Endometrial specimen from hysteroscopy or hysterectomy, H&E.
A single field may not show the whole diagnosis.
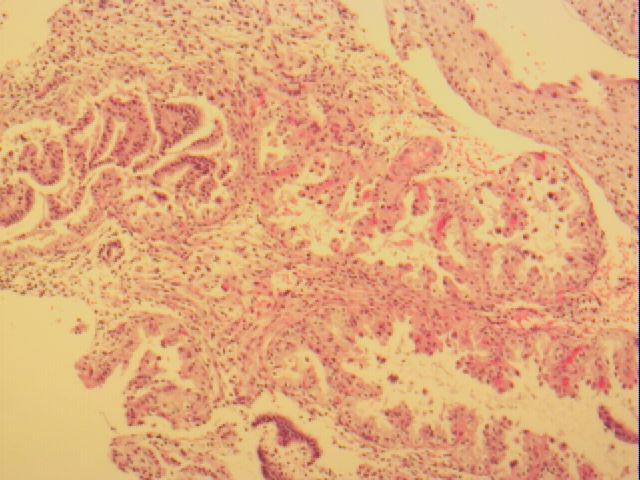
Diagnosis: normal endometrium, secretory (luteal) phase.